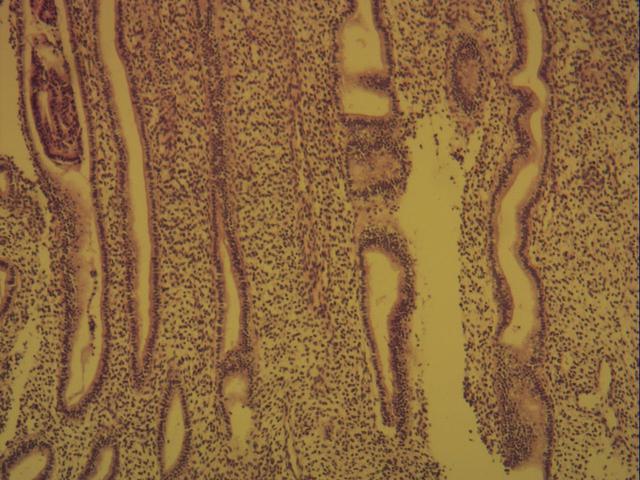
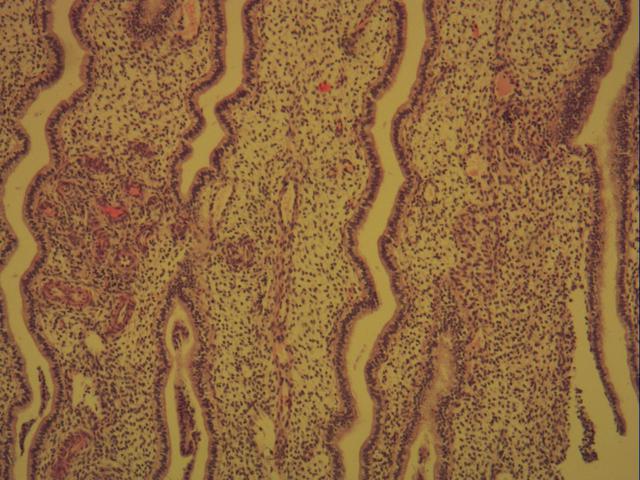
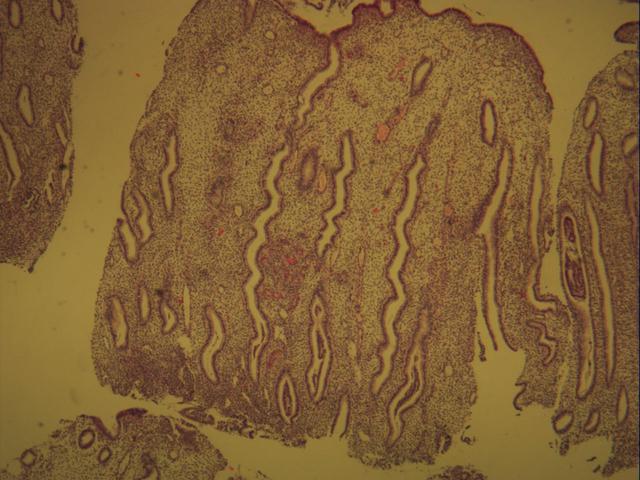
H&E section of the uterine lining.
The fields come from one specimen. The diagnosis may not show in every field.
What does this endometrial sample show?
Normal secretory endometrium.